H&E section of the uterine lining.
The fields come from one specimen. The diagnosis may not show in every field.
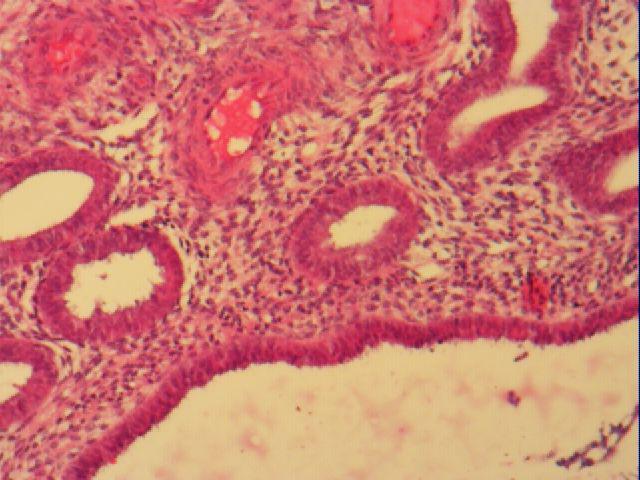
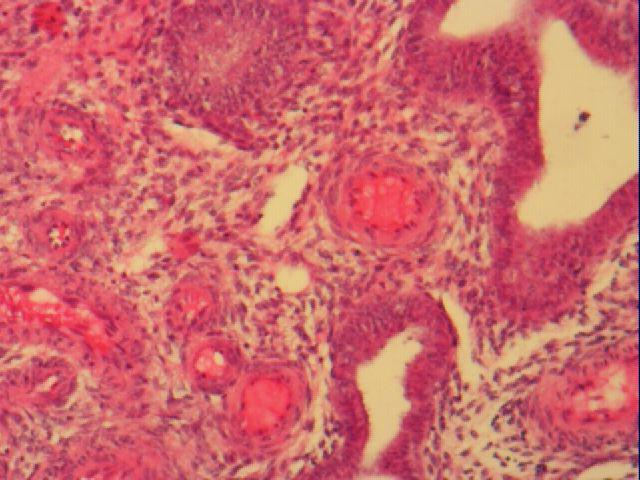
Diagnosis: endometrial polyp.